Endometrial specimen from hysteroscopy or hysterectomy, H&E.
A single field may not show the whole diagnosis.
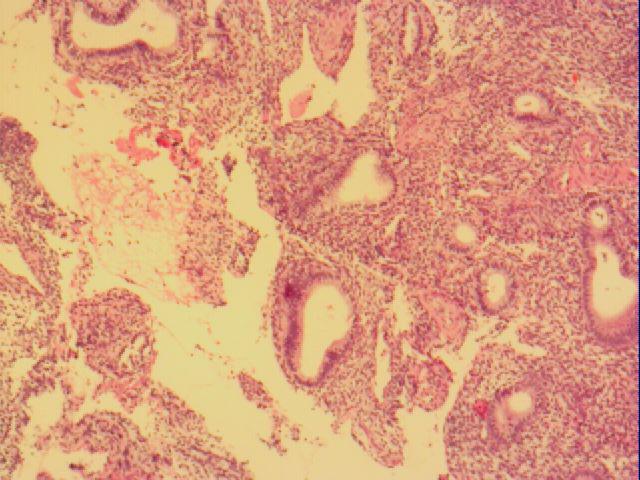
Diagnosis: normal endometrium, proliferative (follicular) phase.